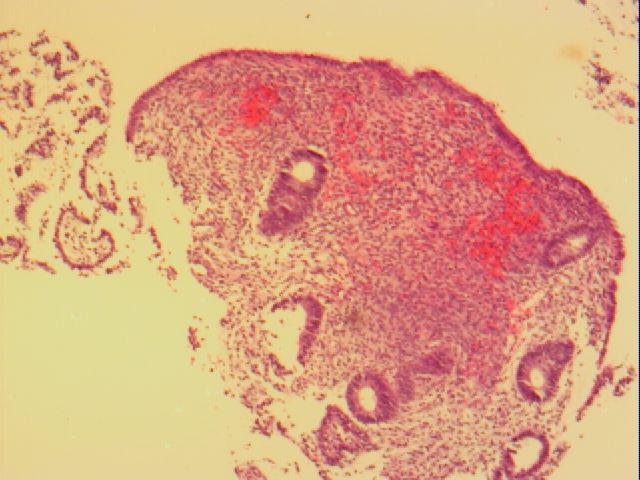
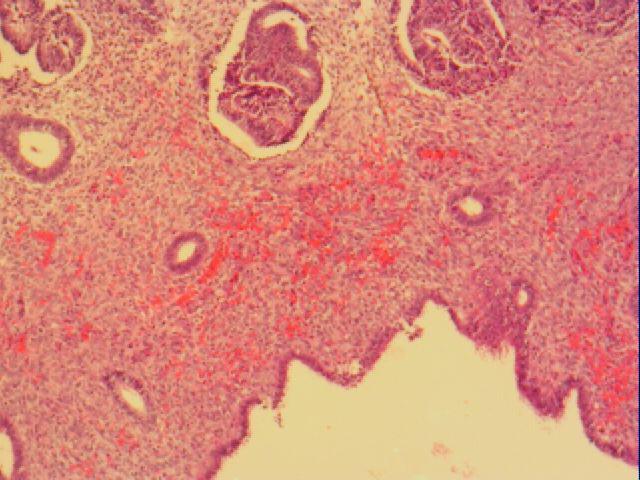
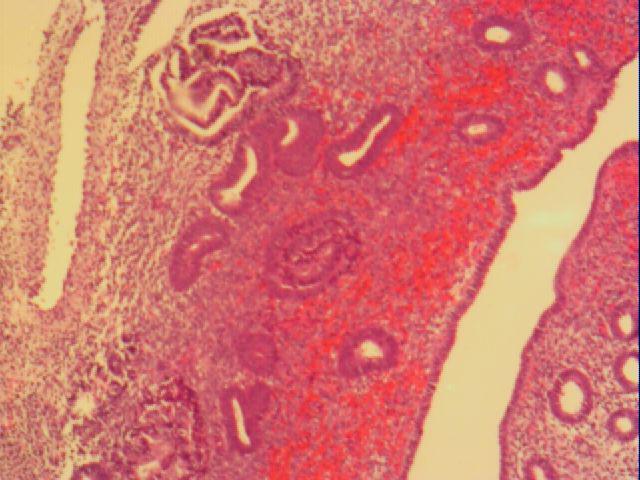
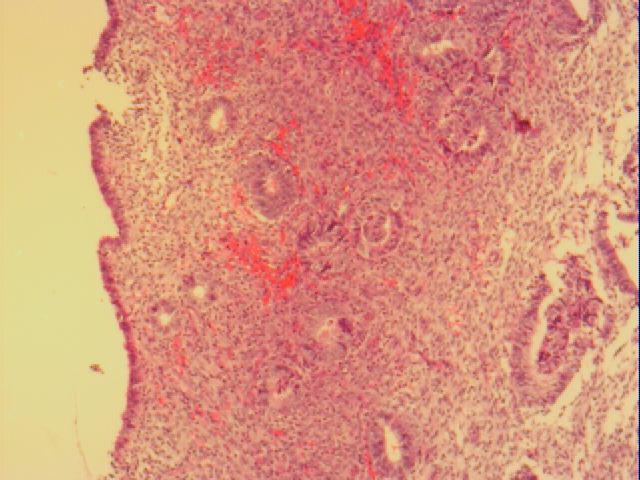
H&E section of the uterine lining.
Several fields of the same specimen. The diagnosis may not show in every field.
Appearances are of a benign endometrial polyp.